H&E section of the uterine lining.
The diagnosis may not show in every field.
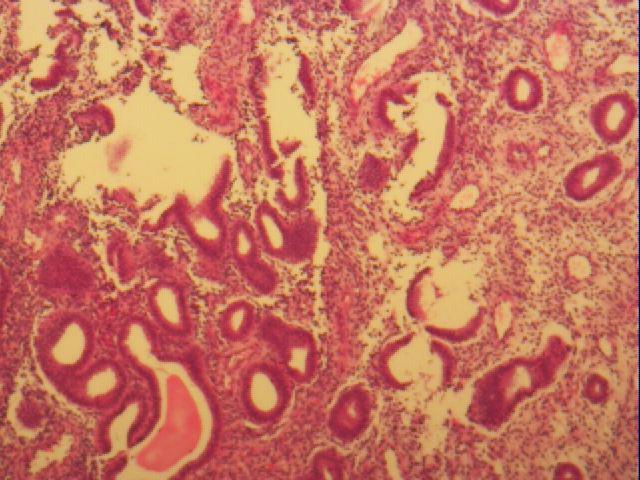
Diagnosis: proliferative-phase endometrium.